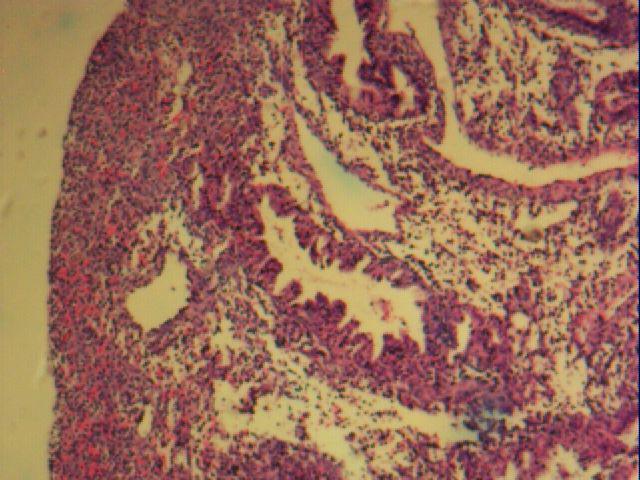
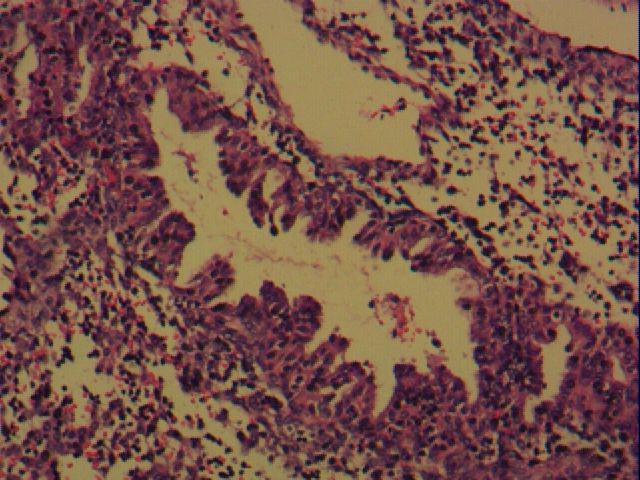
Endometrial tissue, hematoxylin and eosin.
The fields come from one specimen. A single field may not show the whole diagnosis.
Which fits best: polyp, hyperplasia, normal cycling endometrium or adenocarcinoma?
Normal cycling endometrium.
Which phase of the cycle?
Secretory.